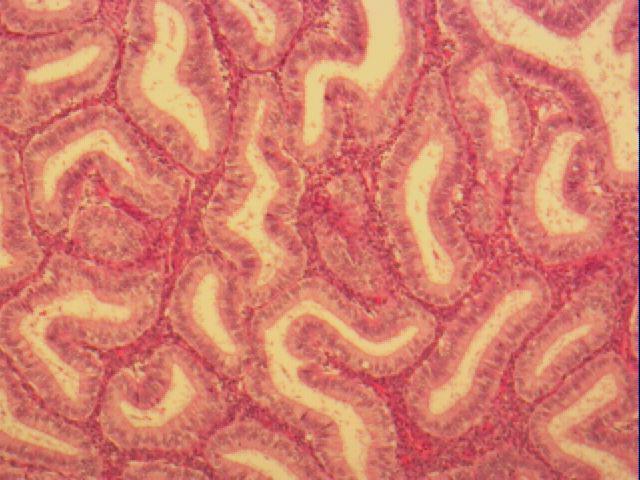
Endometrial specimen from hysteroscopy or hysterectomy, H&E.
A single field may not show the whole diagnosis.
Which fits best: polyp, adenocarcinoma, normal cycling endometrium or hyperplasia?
Normal cycling endometrium.
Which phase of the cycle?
Secretory.